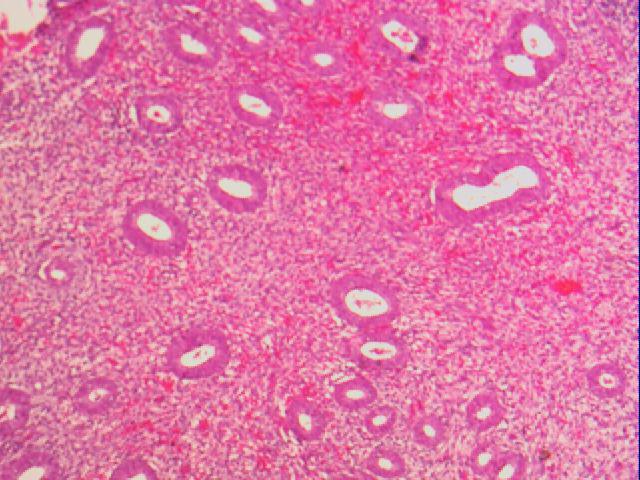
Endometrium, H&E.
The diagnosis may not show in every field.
Impression: normal endometrium, proliferative (follicular) phase.